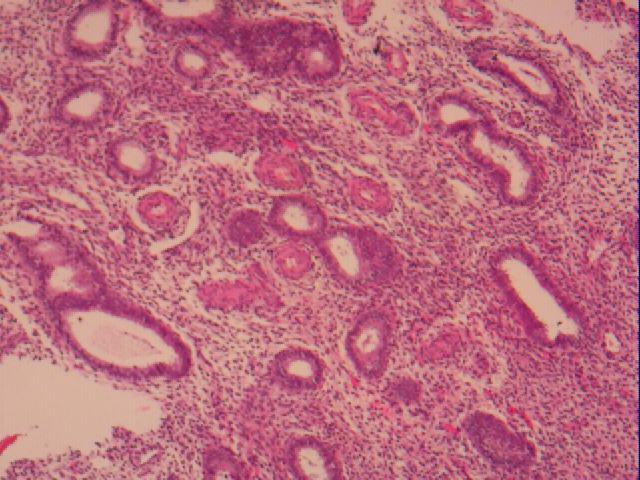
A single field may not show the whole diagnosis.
Endometrium, H&E.
The findings are those of a benign endometrial polyp.